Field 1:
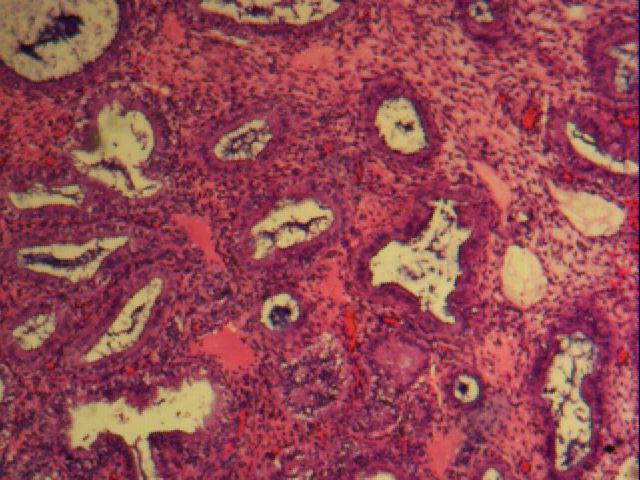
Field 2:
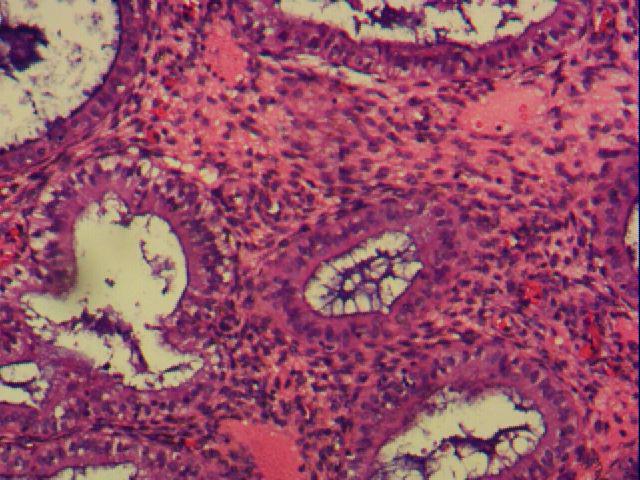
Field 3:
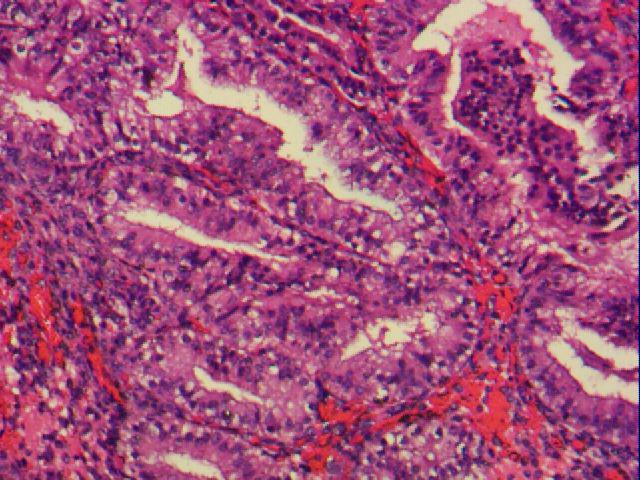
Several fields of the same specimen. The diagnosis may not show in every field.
Endometrial tissue, hematoxylin and eosin.
Diagnosis: normal endometrium, secretory (luteal) phase.